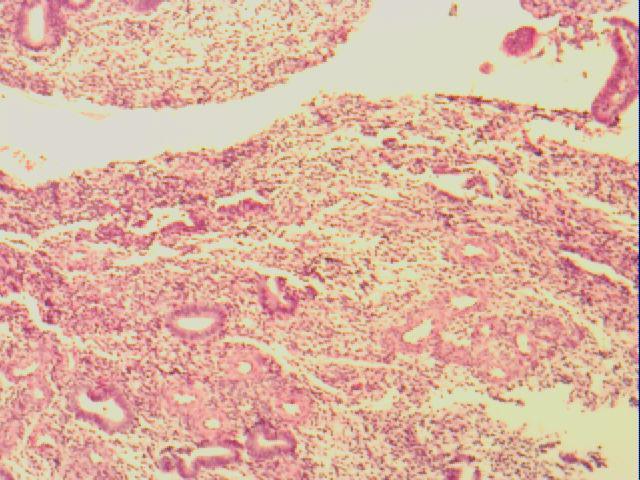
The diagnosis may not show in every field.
H&E section of the uterine lining.
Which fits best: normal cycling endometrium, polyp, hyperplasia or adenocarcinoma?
Polyp.